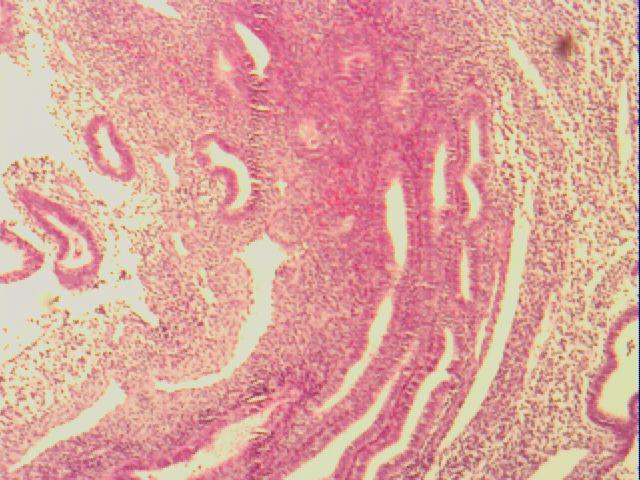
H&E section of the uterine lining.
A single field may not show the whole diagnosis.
Diagnosis: endometrial polyp.